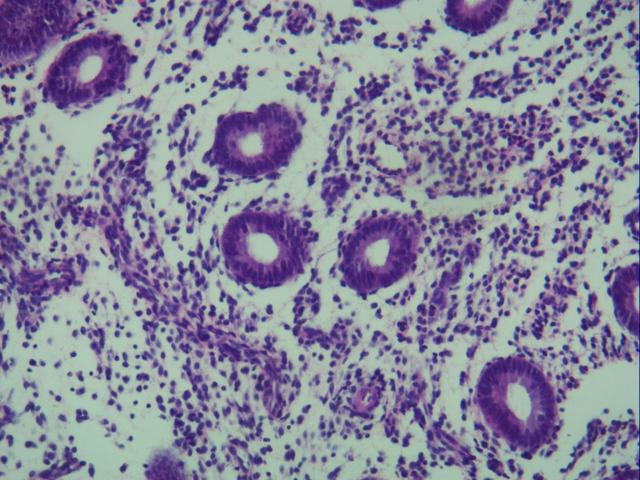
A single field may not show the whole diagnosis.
Endometrial specimen from hysteroscopy or hysterectomy, H&E.
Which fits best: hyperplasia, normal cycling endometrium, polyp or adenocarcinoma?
Normal cycling endometrium.
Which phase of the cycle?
Proliferative.